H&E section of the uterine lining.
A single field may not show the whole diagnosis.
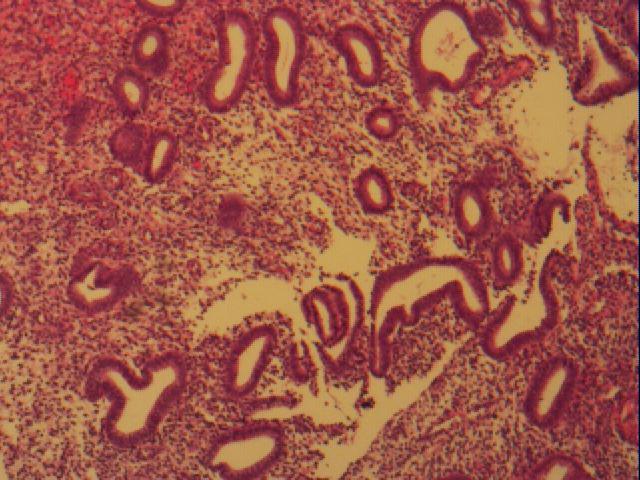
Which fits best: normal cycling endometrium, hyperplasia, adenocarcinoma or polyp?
Polyp.